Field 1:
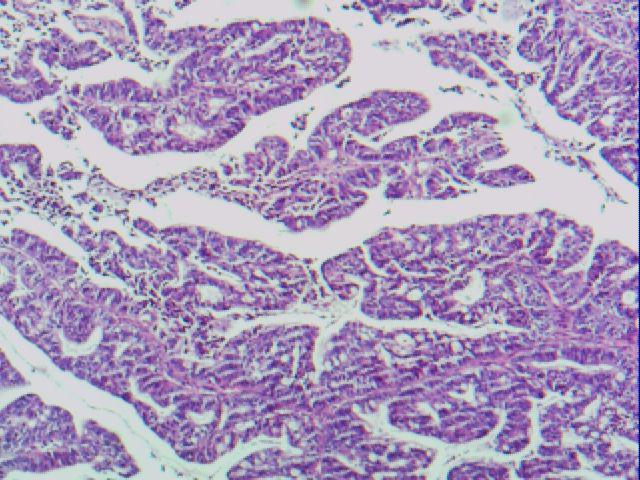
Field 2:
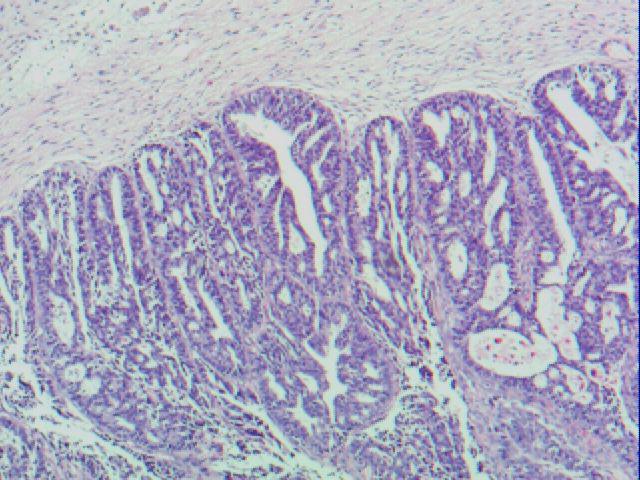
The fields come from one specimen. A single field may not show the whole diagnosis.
Endometrial specimen from hysteroscopy or hysterectomy, H&E.
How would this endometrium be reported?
Adenocarcinoma of the endometrium.